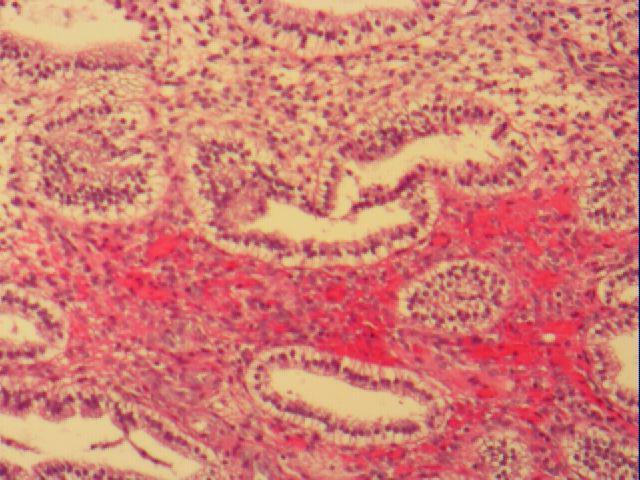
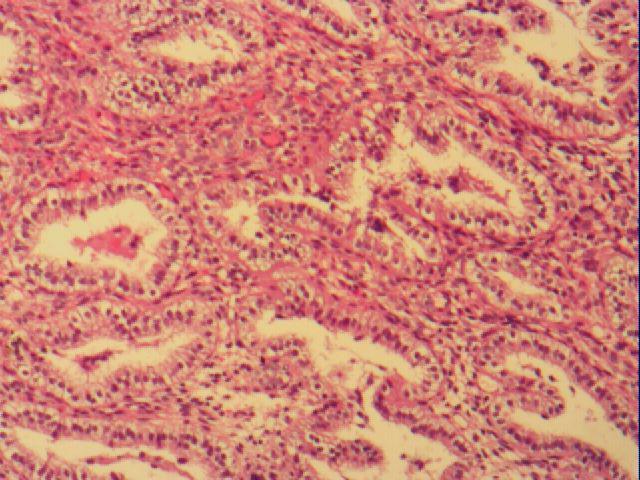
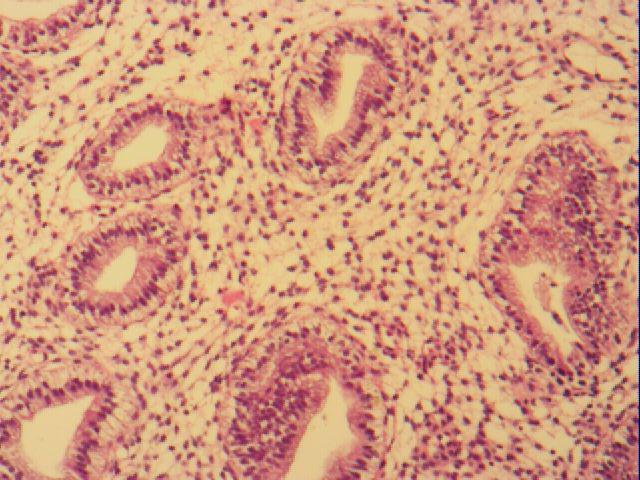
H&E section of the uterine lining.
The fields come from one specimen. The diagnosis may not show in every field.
Impression: normal secretory endometrium.